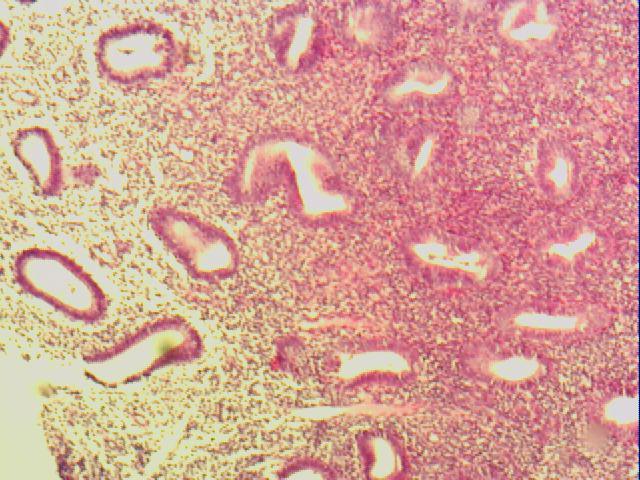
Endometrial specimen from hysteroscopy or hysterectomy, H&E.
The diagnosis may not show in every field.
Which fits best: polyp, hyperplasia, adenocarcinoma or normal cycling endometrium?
Normal cycling endometrium.
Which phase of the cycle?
Proliferative.